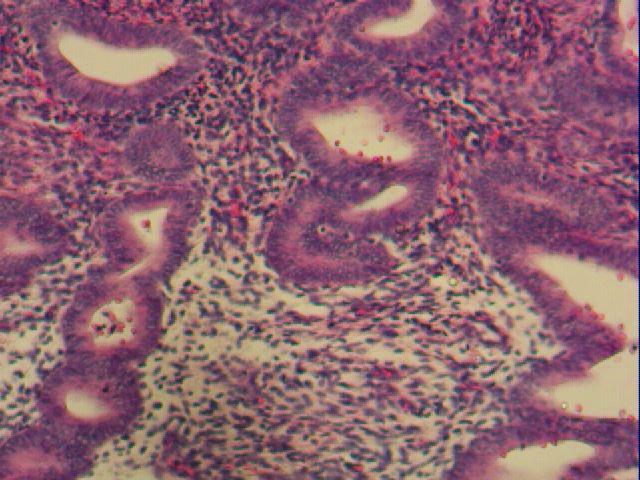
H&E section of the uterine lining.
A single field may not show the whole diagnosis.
The tissue shows proliferative-phase endometrium.